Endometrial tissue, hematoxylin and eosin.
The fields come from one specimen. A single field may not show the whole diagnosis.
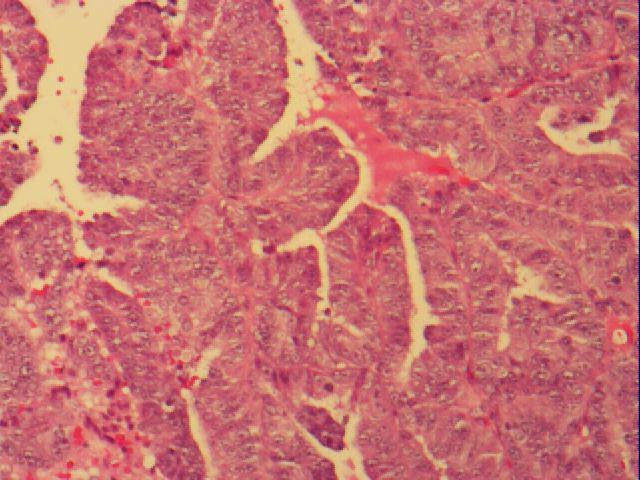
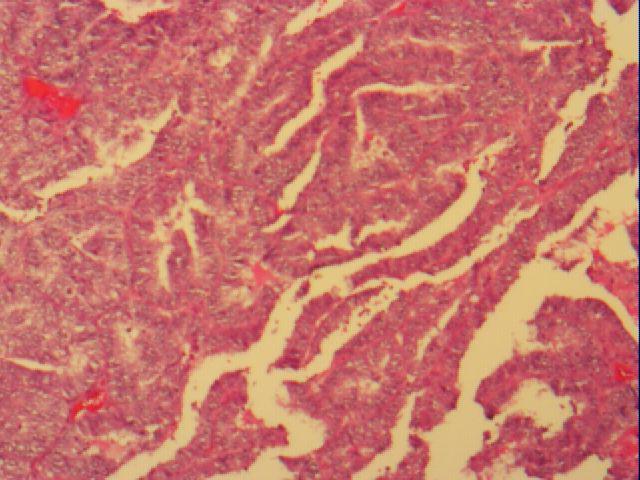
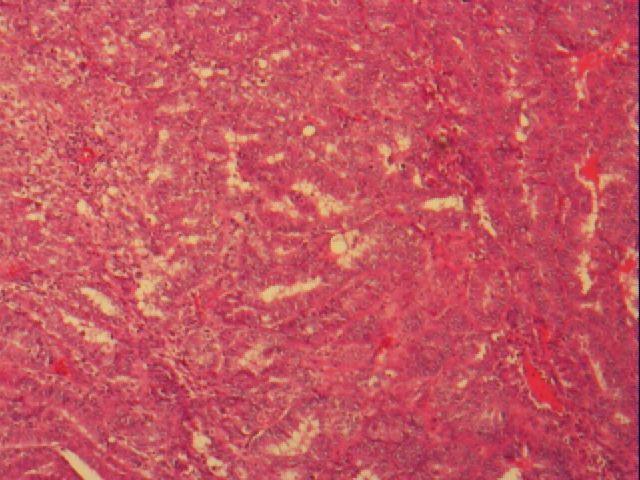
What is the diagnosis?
Adenocarcinoma of the endometrium.